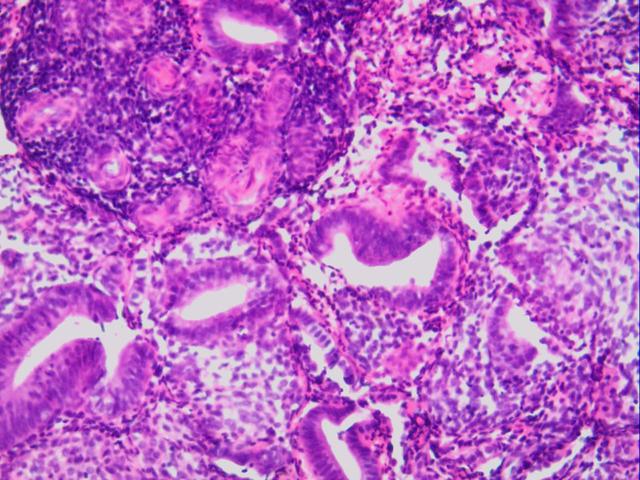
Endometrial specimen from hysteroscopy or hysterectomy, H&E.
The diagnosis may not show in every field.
Diagnosis: benign endometrial polyp.